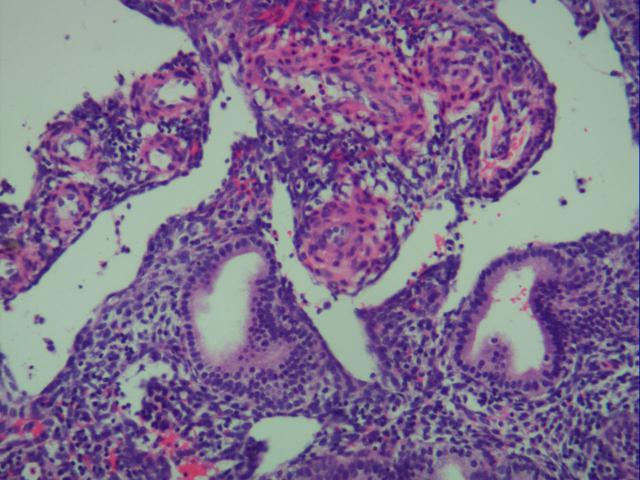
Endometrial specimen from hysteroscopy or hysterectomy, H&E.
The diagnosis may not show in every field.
Impression: benign endometrial polyp.